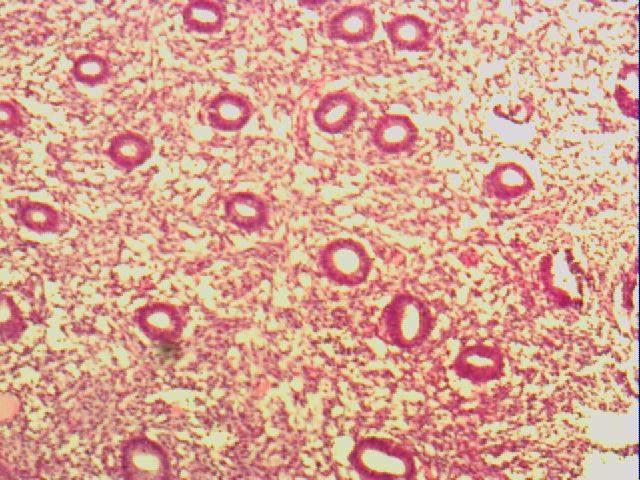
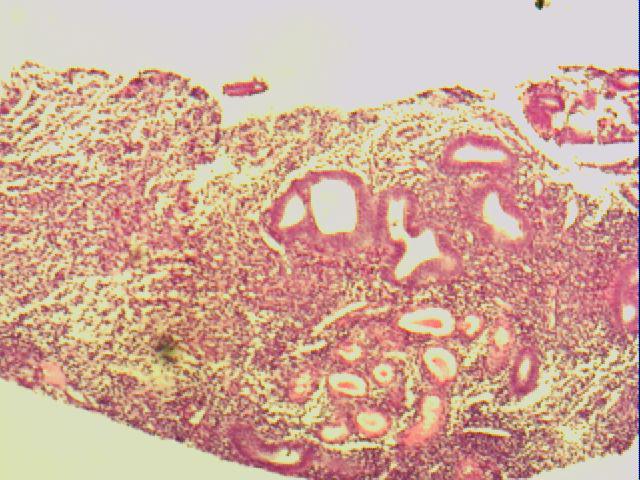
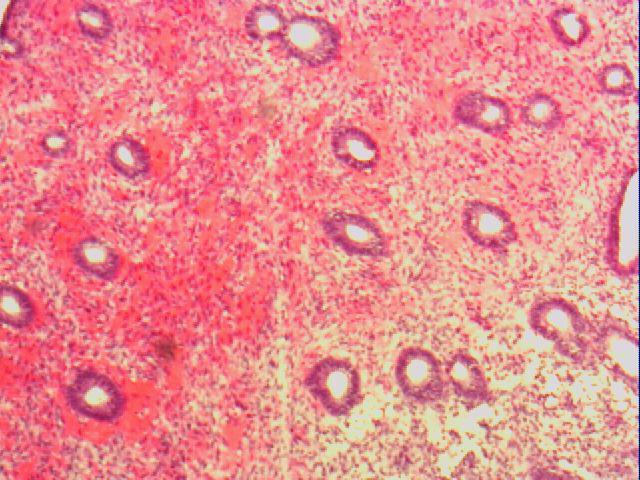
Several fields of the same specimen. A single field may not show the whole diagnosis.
Endometrial specimen from hysteroscopy or hysterectomy, H&E.
The findings are those of an endometrial polyp.